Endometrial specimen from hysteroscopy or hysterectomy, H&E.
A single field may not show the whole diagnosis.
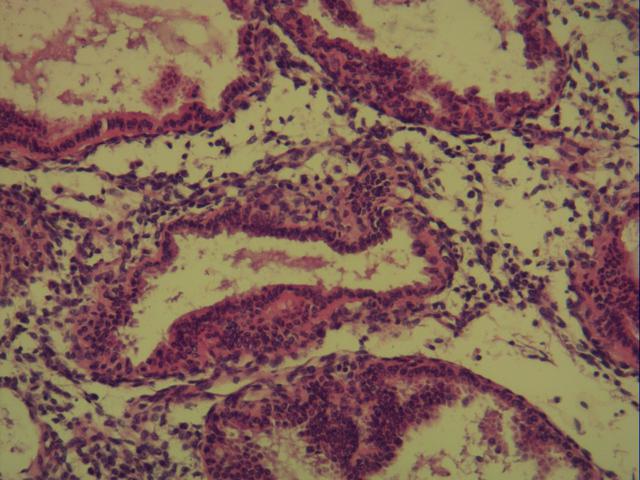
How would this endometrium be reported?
Secretory-phase endometrium.